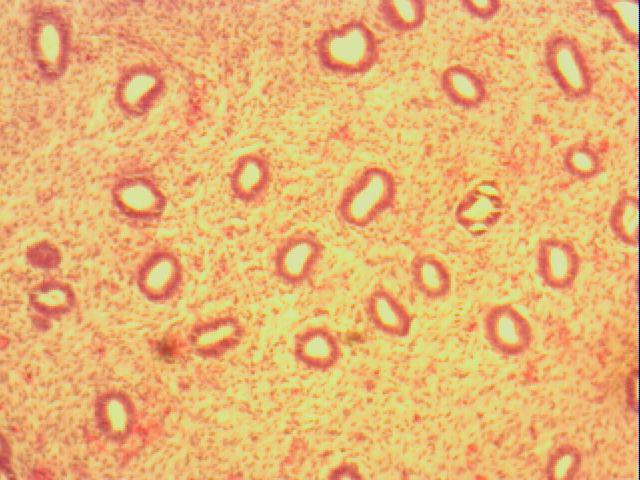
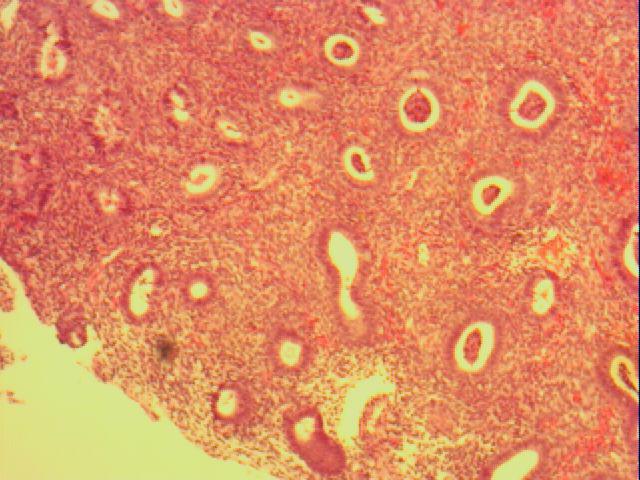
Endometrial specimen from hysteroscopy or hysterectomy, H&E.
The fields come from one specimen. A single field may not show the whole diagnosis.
Diagnosis: benign endometrial polyp.